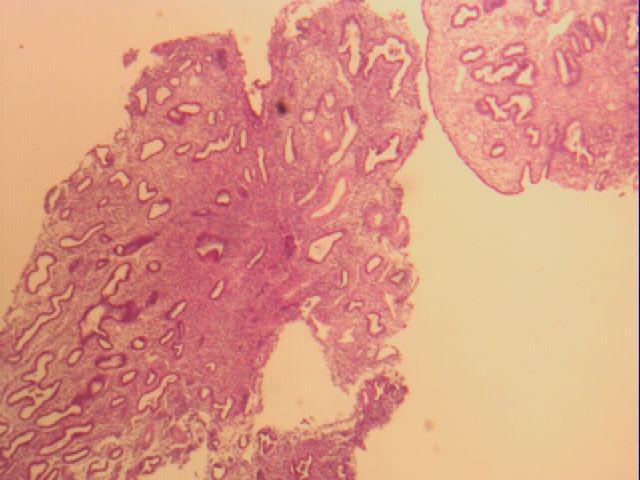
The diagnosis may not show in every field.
Endometrial specimen from hysteroscopy or hysterectomy, H&E.
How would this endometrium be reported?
Normal endometrium, secretory (luteal) phase.